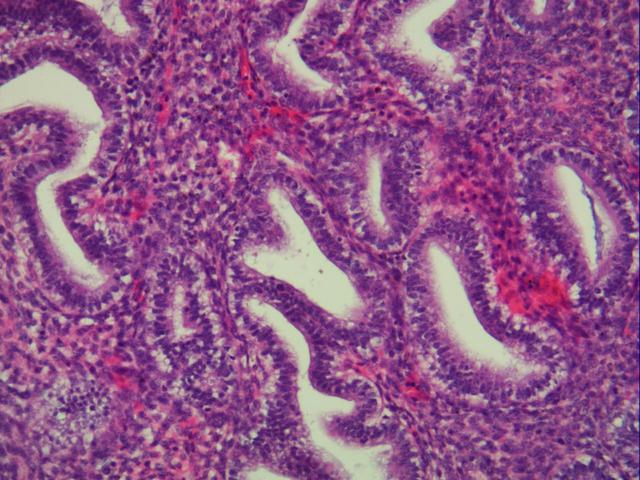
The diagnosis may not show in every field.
Endometrium, H&E.
The tissue shows normal endometrium, secretory (luteal) phase.